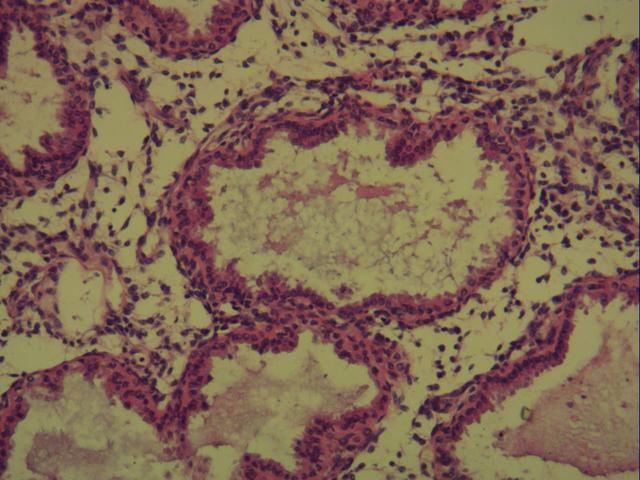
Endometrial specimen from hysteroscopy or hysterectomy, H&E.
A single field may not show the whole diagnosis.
Appearances are of normal endometrium, secretory (luteal) phase.